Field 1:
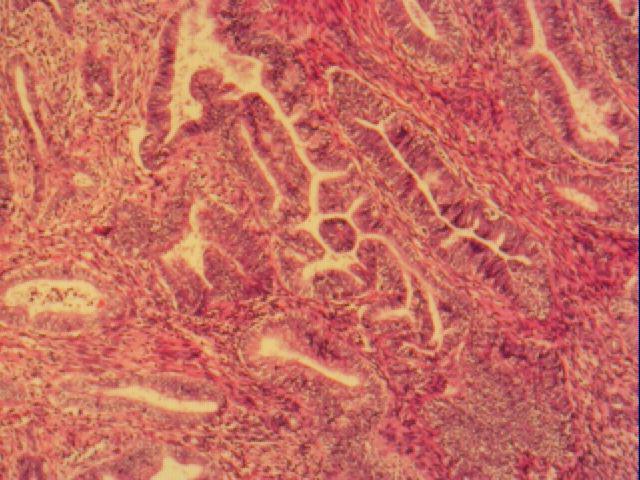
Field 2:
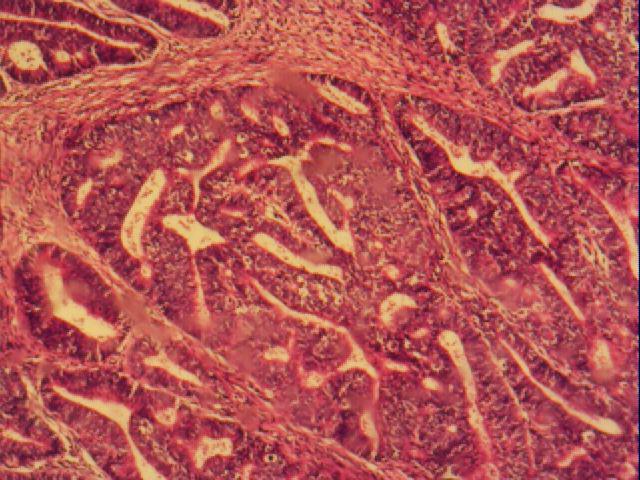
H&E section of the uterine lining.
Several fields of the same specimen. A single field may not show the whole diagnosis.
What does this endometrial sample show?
Adenocarcinoma of the endometrium.